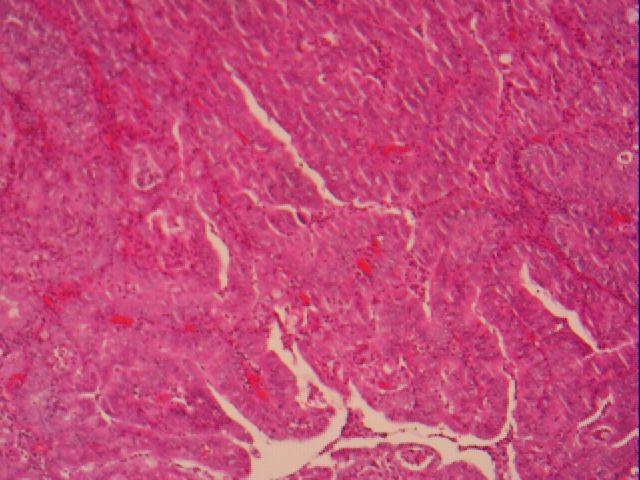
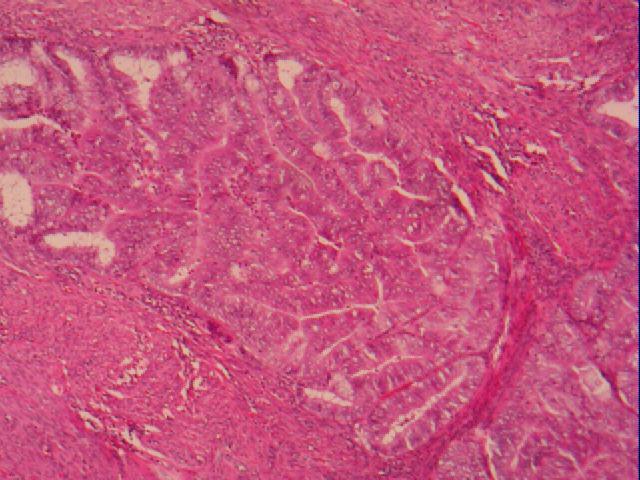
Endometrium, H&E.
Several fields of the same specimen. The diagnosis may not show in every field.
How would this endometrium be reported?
Adenocarcinoma of the endometrium.